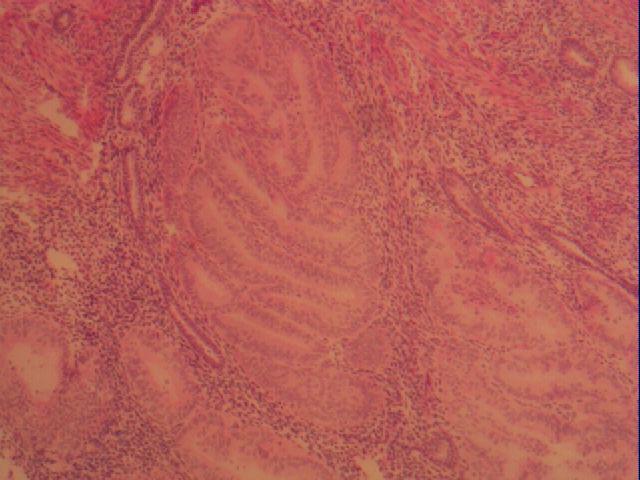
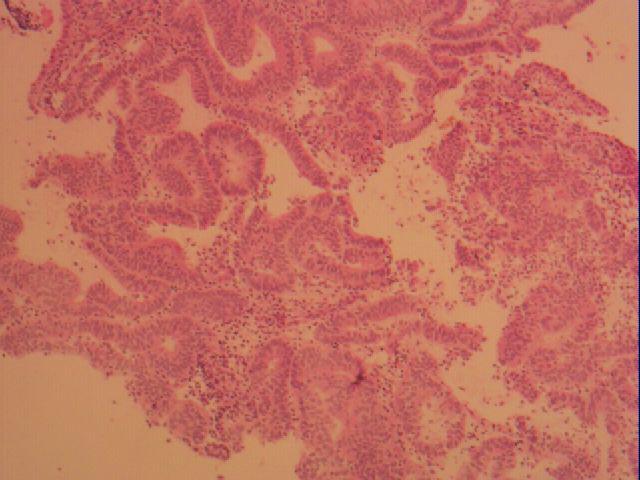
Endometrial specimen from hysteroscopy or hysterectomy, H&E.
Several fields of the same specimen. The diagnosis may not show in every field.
Impression: endometrial adenocarcinoma.